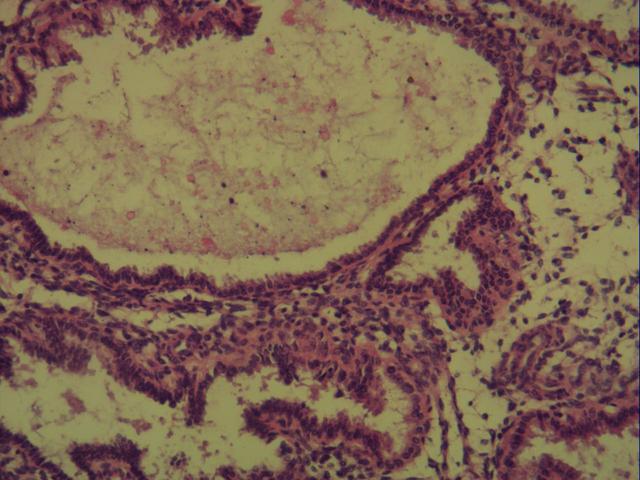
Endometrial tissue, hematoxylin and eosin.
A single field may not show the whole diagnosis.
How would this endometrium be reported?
Secretory-phase endometrium.